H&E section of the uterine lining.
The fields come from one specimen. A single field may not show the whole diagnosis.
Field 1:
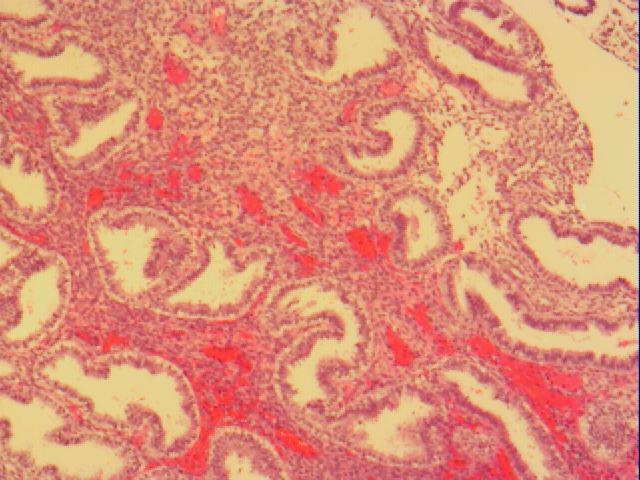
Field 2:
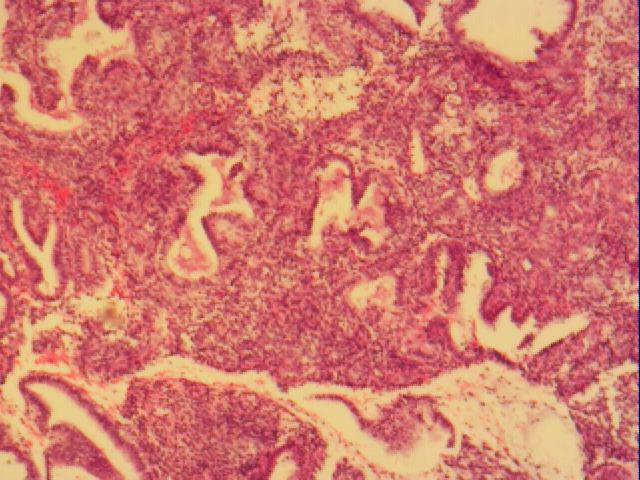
The findings are those of secretory-phase endometrium.